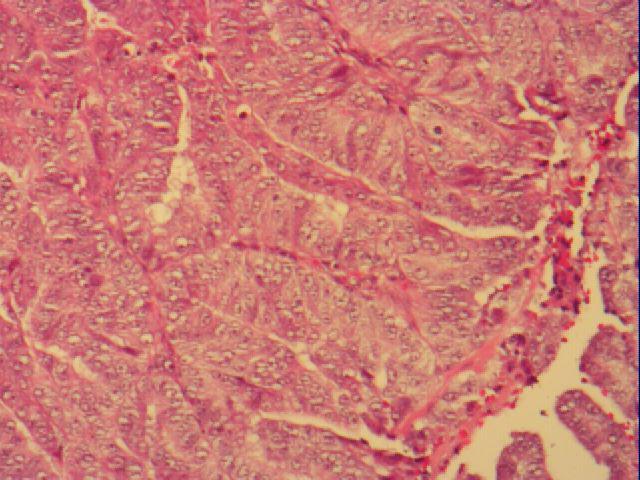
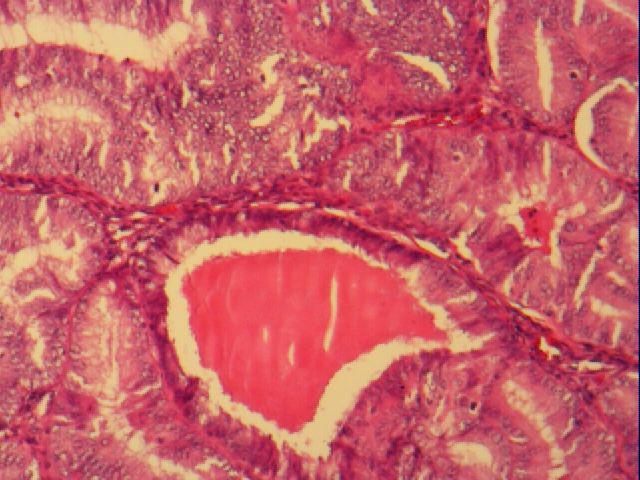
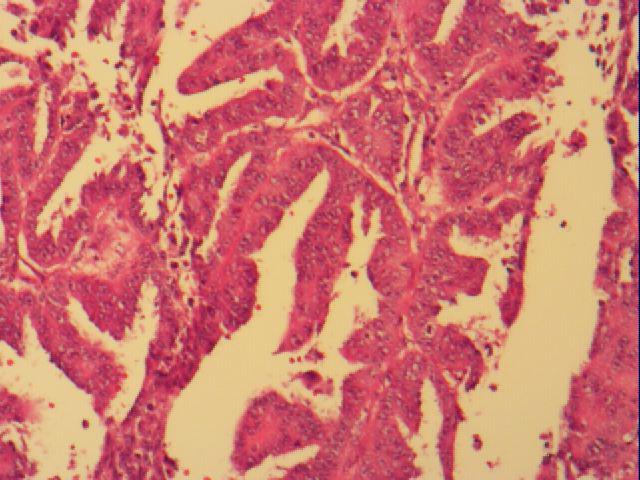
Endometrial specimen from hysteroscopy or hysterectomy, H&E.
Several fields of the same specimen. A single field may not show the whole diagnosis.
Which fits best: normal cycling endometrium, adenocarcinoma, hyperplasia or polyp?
Adenocarcinoma.